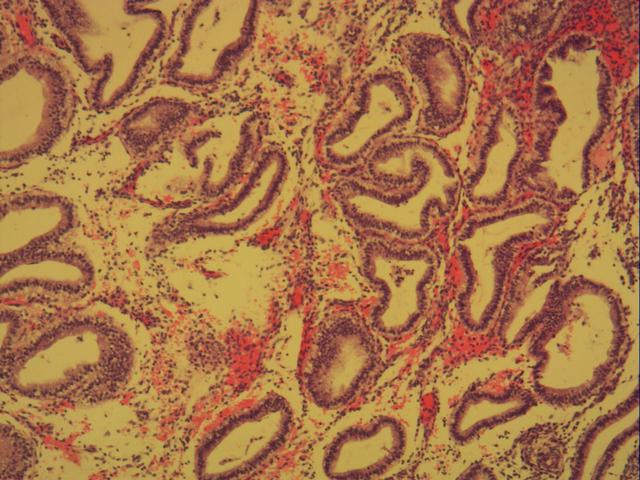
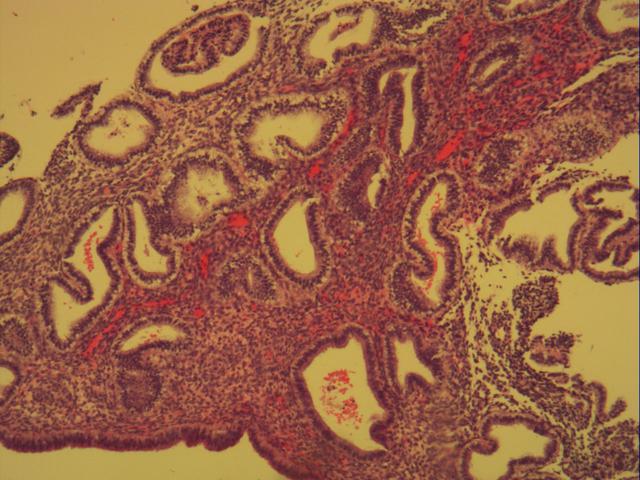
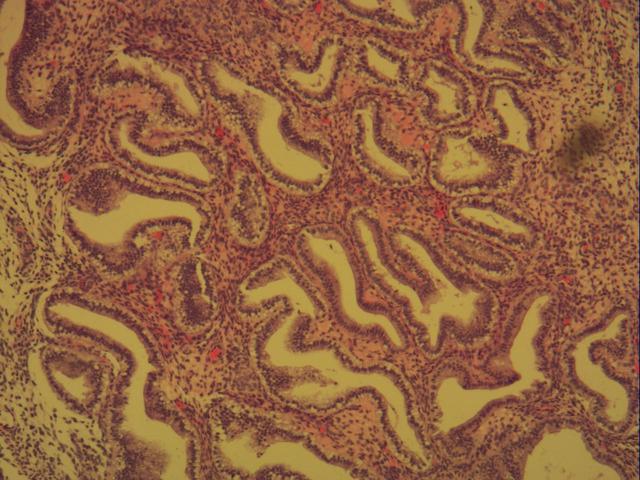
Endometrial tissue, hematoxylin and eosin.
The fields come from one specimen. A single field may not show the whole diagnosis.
Appearances are of normal endometrium, secretory (luteal) phase.